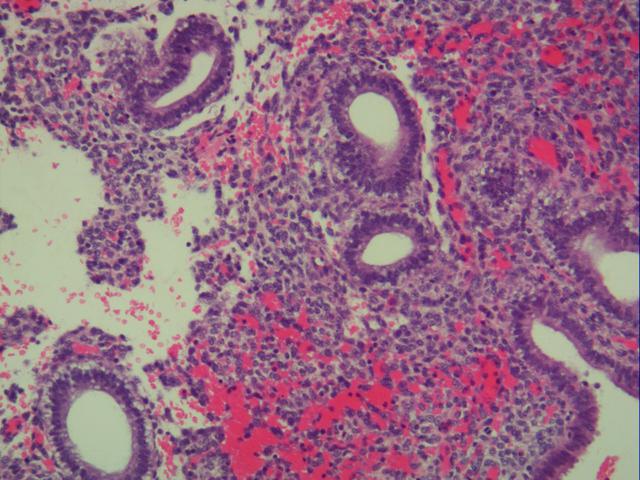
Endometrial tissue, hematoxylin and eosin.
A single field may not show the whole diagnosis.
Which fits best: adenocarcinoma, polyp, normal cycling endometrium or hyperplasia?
Normal cycling endometrium.
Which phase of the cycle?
Secretory.